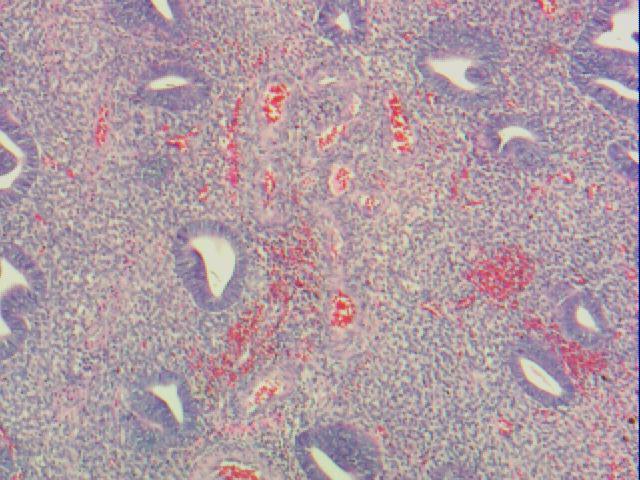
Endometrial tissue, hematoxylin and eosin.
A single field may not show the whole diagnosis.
Impression: endometrial polyp.